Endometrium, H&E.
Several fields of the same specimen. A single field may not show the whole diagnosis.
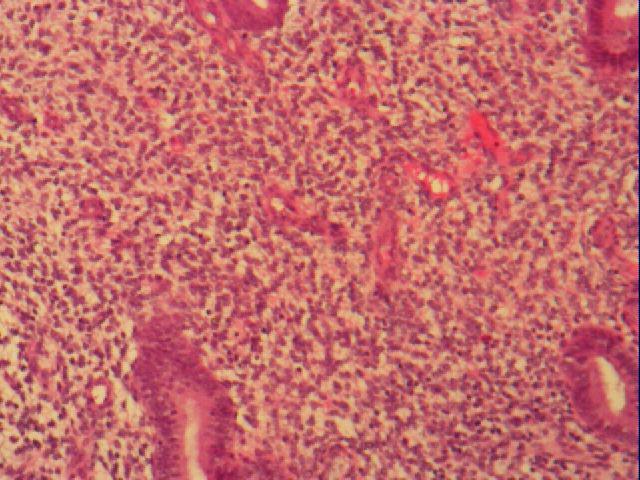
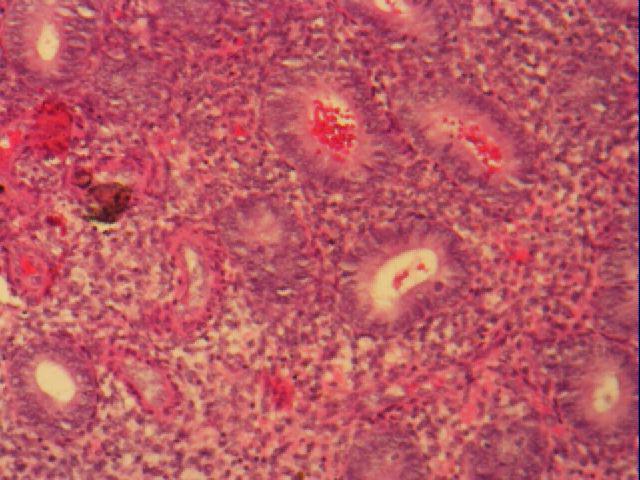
The findings are those of a benign endometrial polyp.